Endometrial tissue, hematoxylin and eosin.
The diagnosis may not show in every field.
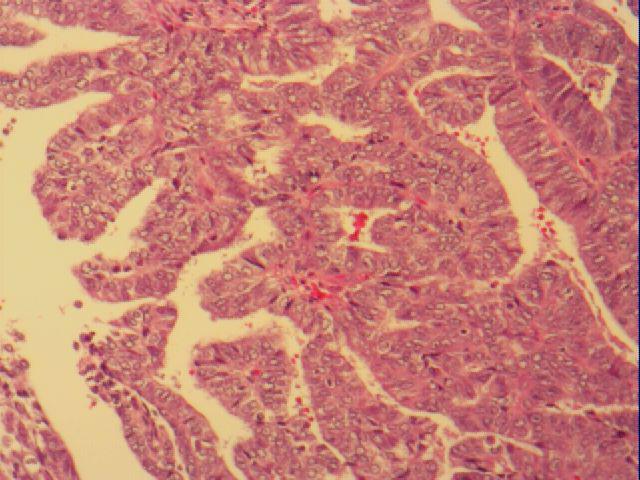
Impression: endometrial adenocarcinoma.